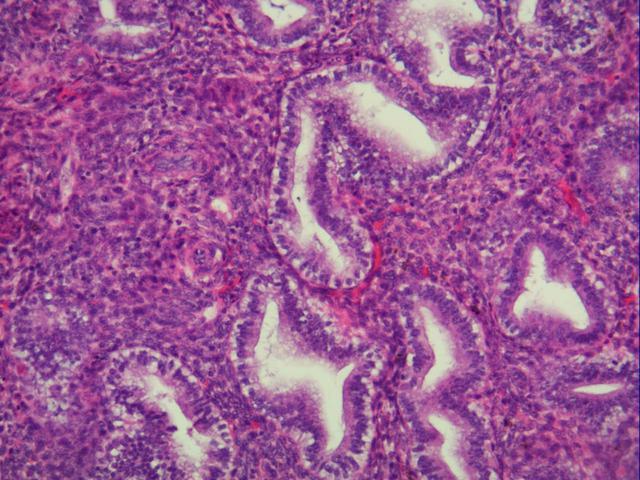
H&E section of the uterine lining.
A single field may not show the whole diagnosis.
Appearances are of secretory-phase endometrium.